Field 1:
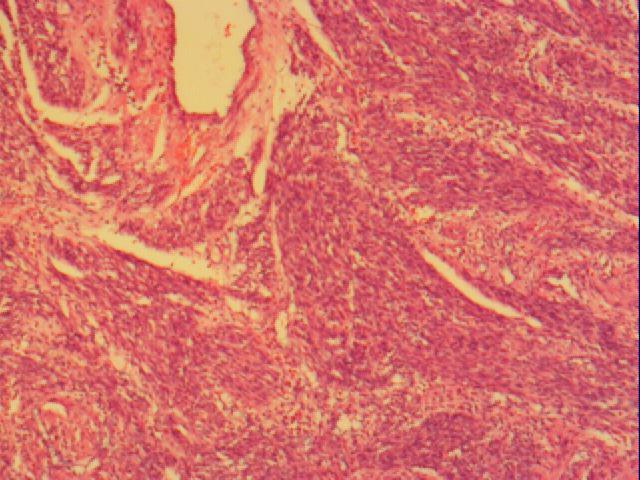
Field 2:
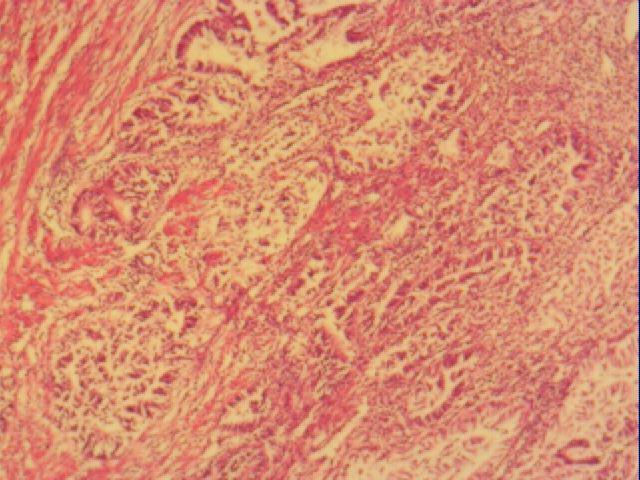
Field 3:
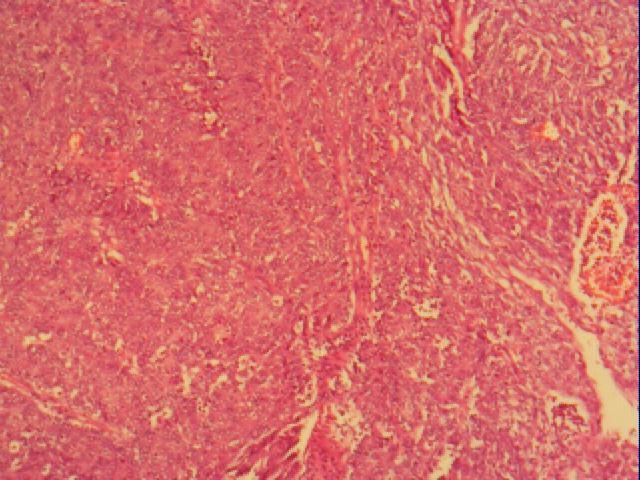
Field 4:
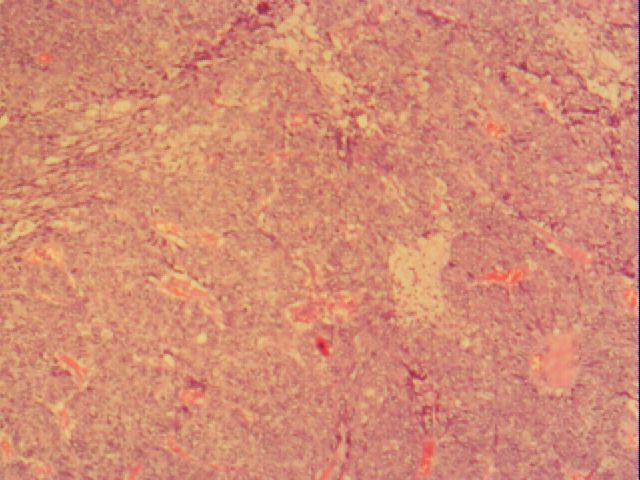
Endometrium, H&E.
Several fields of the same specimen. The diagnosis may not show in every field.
The findings are those of adenocarcinoma of the endometrium.